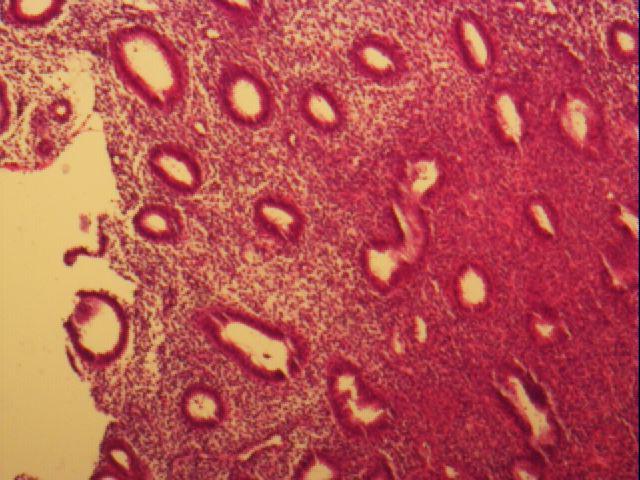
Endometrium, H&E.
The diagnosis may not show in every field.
Diagnosis: normal proliferative endometrium.